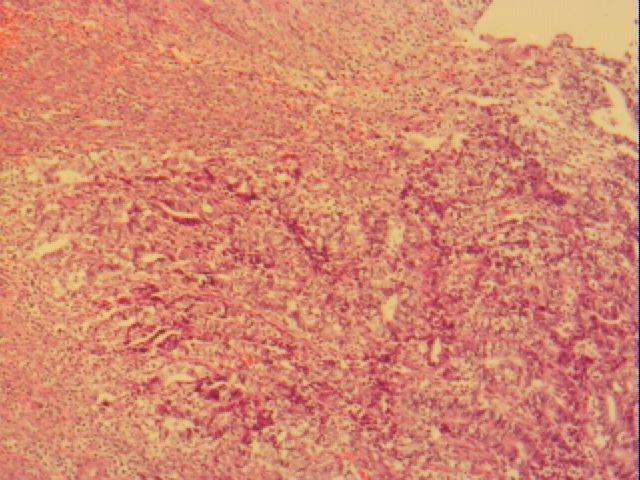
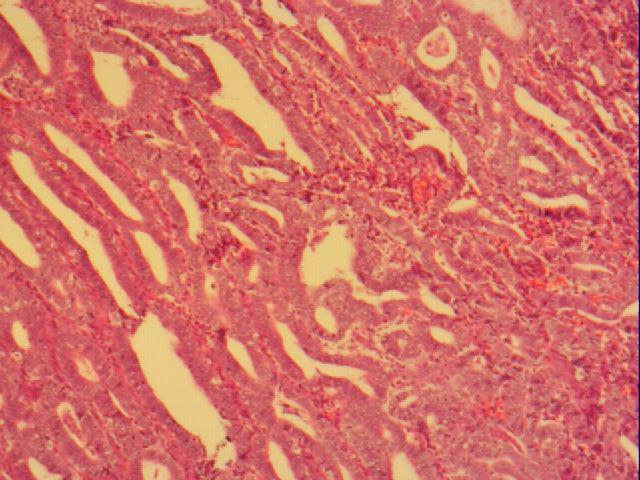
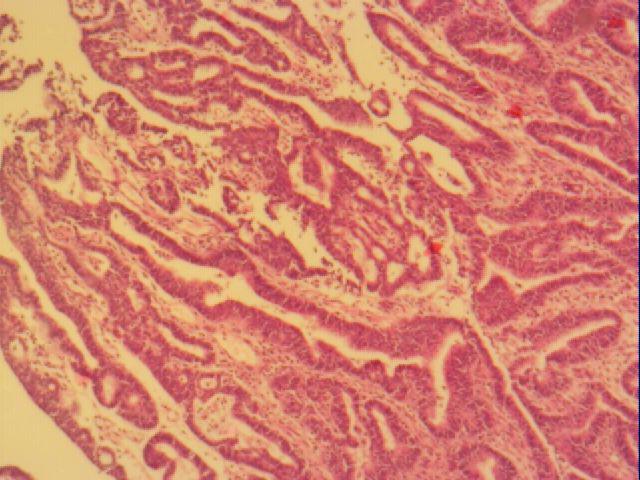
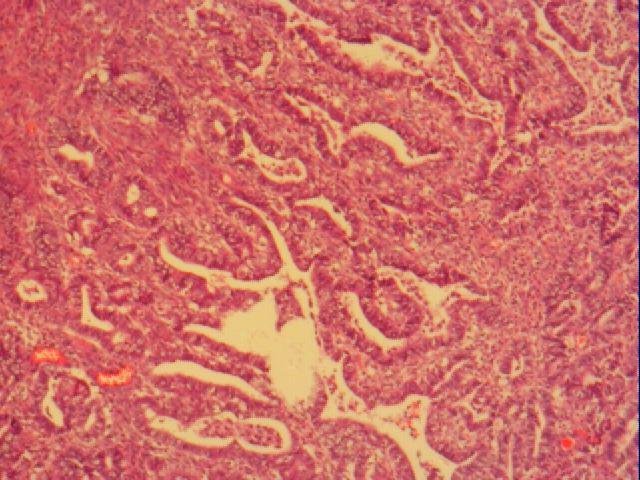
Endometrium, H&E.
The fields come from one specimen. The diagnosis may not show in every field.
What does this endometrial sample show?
Adenocarcinoma of the endometrium.